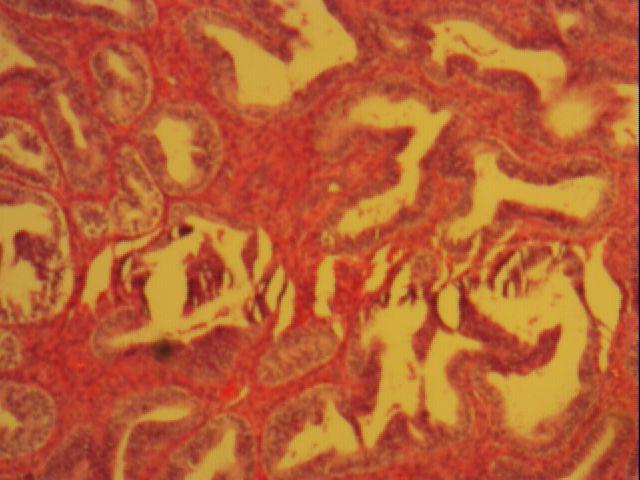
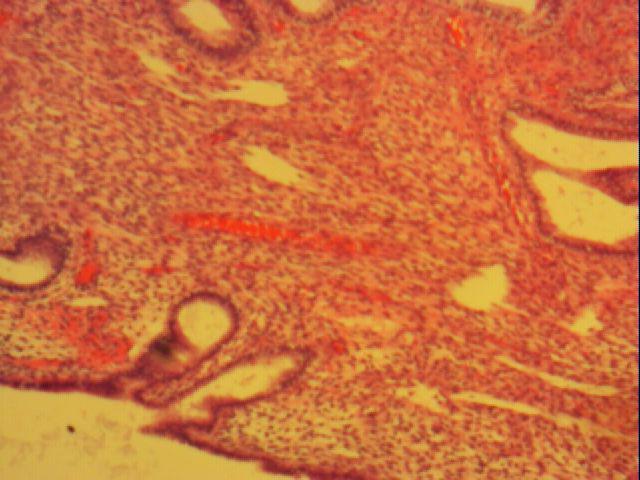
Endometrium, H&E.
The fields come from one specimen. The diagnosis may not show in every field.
The tissue shows an endometrial polyp.